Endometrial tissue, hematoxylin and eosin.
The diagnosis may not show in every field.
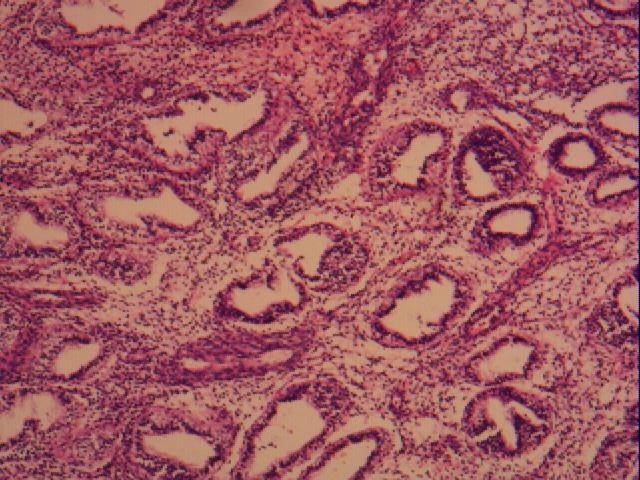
Appearances are of normal endometrium, secretory (luteal) phase.